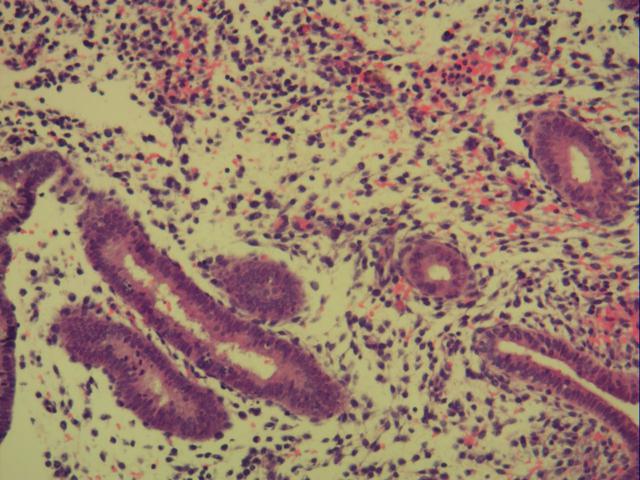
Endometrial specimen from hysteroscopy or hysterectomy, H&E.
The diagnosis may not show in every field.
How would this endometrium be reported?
Proliferative-phase endometrium.